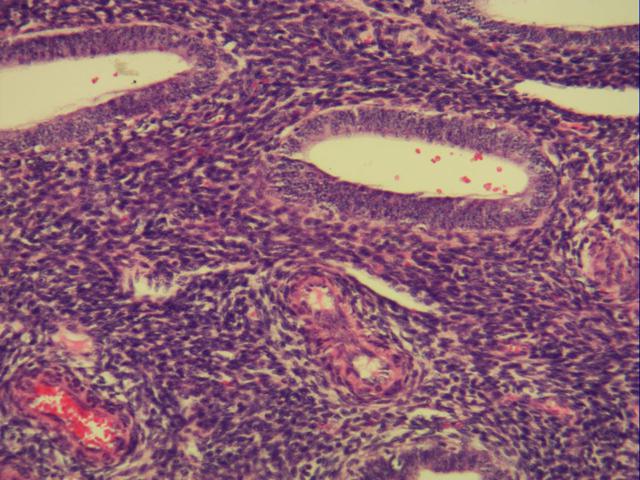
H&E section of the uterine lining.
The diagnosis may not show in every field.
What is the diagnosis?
Endometrial polyp.